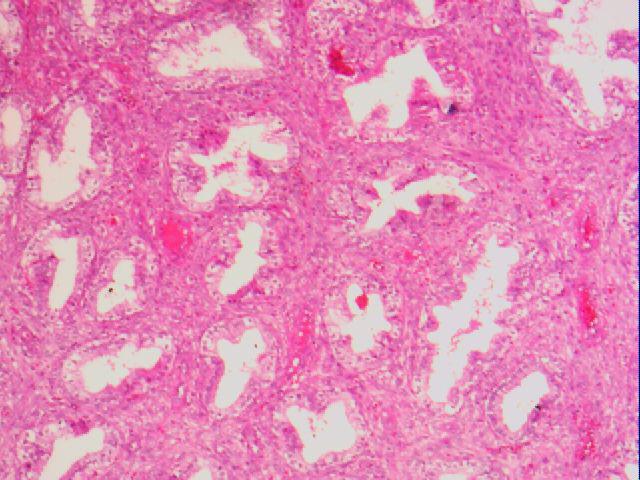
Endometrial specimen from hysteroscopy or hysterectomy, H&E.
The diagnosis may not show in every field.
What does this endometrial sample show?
Normal endometrium, secretory (luteal) phase.